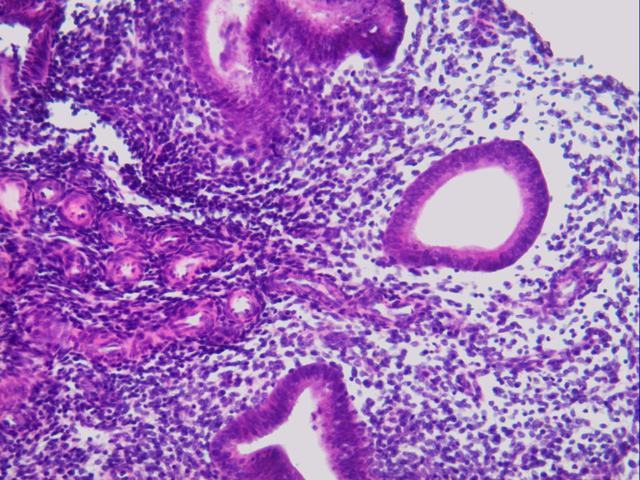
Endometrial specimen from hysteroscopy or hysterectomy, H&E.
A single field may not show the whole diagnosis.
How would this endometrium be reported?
Endometrial polyp.